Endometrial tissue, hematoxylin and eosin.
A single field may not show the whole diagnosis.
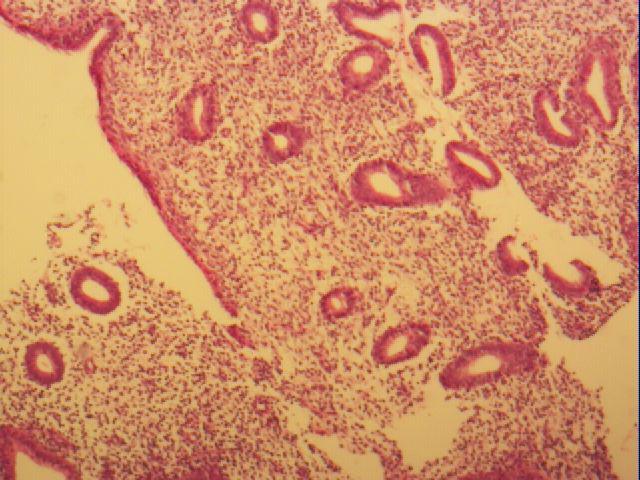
Impression: proliferative-phase endometrium.